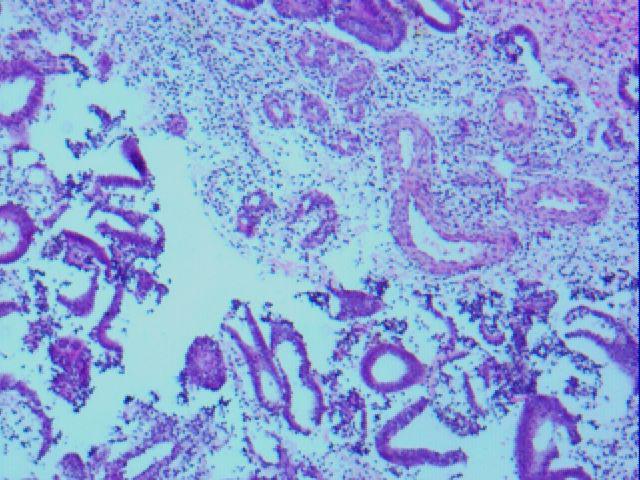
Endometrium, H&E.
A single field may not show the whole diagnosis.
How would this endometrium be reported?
Benign endometrial polyp.